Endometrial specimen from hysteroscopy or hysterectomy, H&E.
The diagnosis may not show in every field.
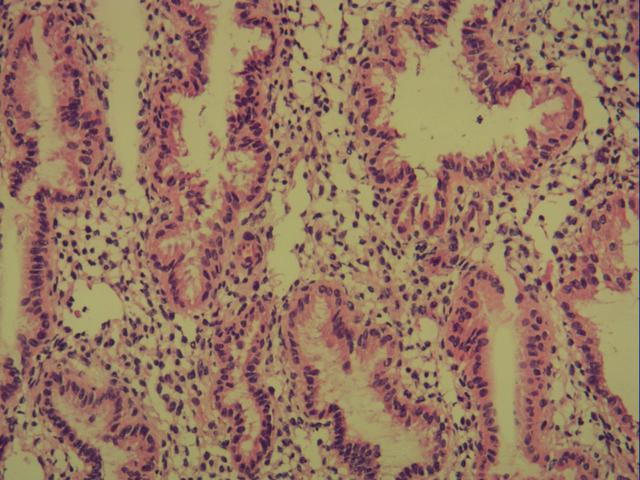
The tissue shows normal secretory endometrium.